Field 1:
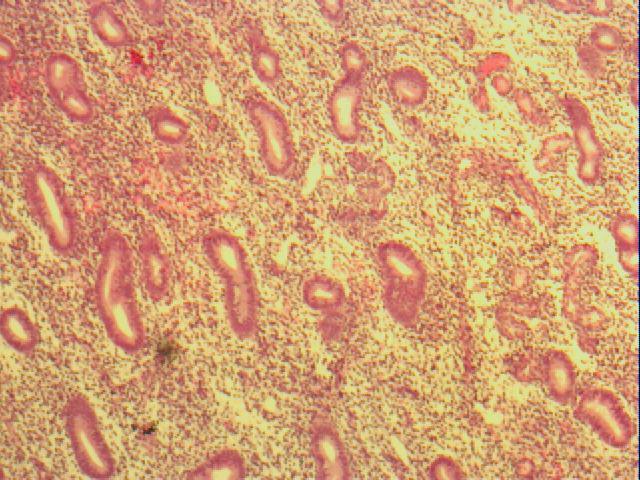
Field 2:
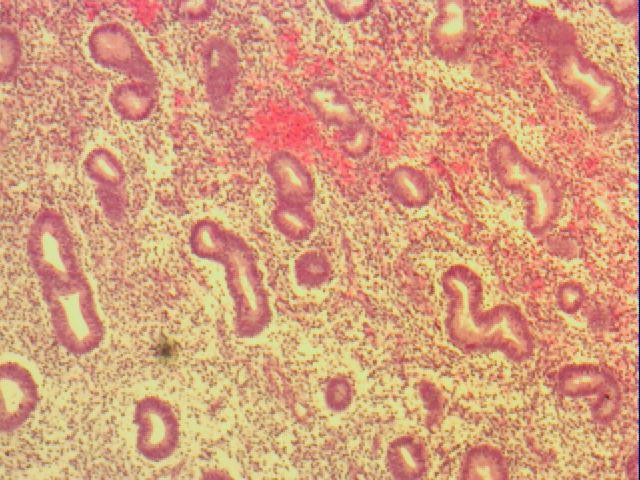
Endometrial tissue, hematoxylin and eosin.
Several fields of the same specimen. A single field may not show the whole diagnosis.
The tissue shows an endometrial polyp.